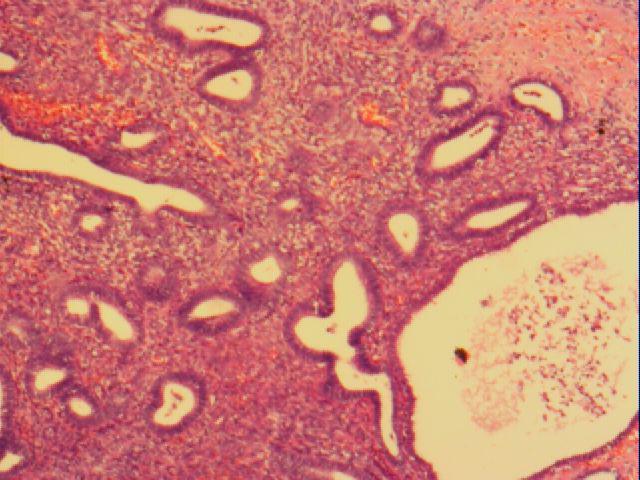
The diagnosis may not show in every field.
Endometrial tissue, hematoxylin and eosin.
Impression: endometrial polyp.